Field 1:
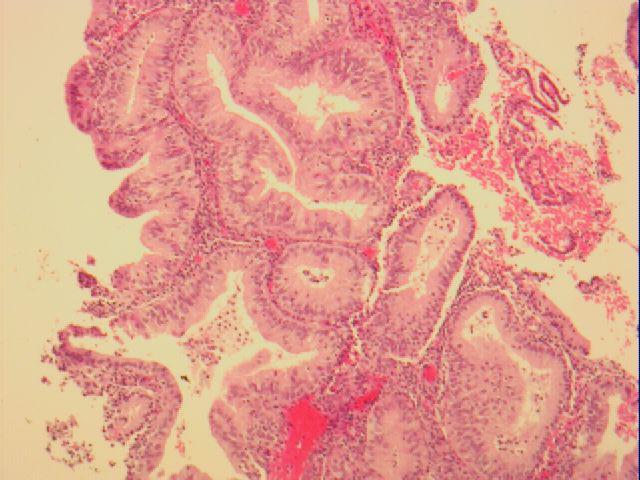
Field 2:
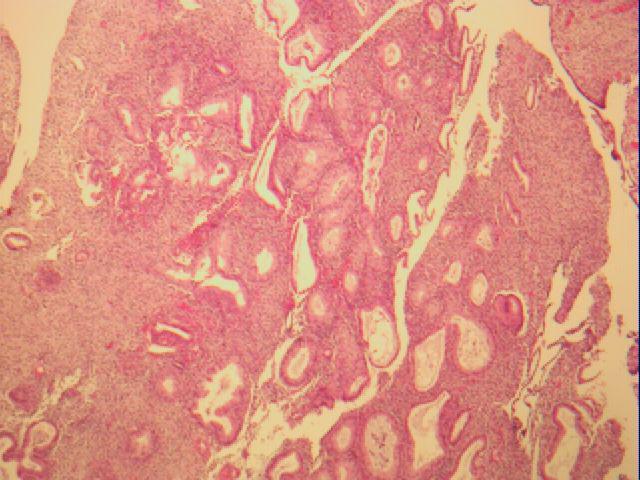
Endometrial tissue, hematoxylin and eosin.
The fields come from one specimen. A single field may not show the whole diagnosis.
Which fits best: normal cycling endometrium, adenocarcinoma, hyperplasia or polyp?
Hyperplasia.
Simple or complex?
Complex.